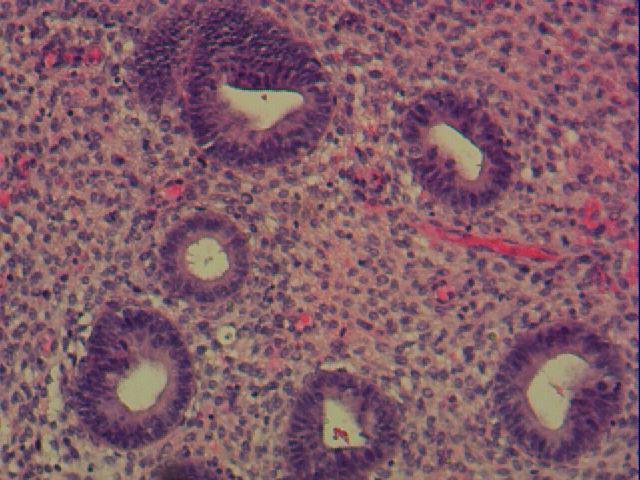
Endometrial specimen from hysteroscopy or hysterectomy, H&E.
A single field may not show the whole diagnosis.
The tissue shows normal proliferative endometrium.